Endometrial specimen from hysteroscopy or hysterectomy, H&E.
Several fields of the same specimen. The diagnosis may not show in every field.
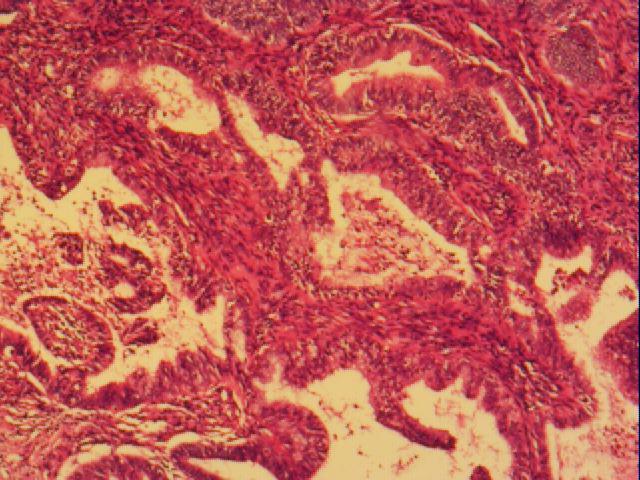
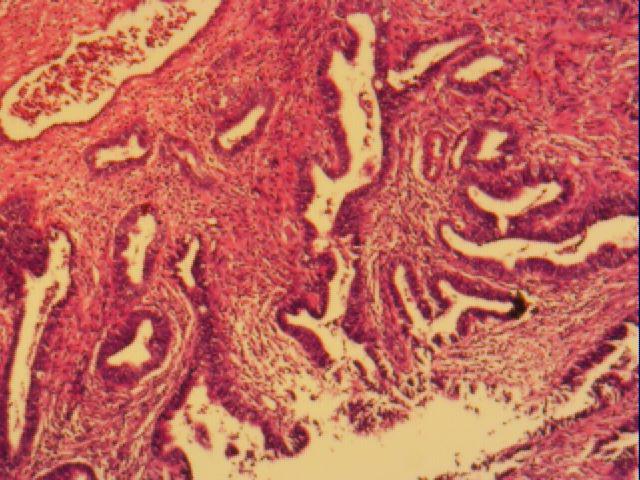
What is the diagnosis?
Adenocarcinoma of the endometrium.